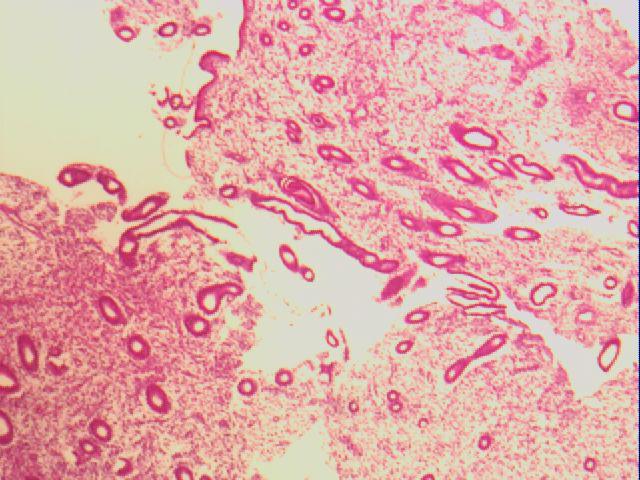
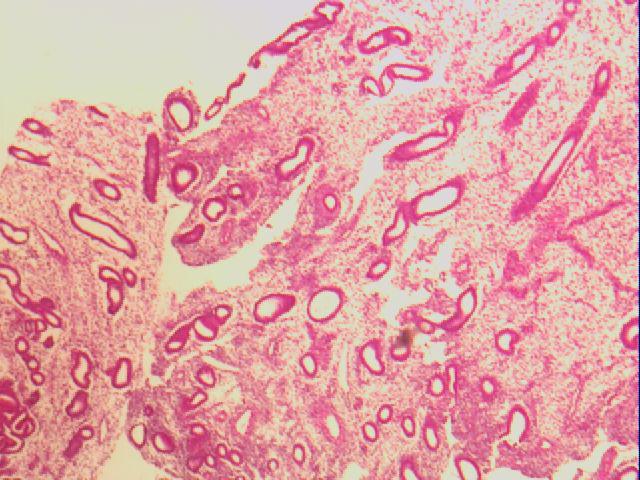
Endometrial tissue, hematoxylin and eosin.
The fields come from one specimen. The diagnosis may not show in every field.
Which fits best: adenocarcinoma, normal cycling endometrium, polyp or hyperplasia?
Normal cycling endometrium.
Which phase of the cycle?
Proliferative.